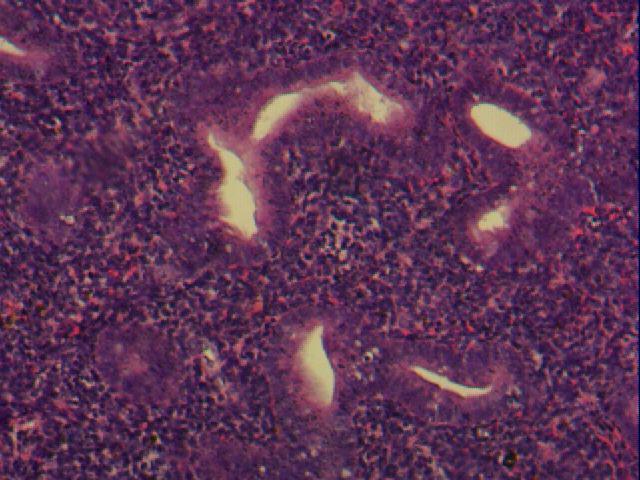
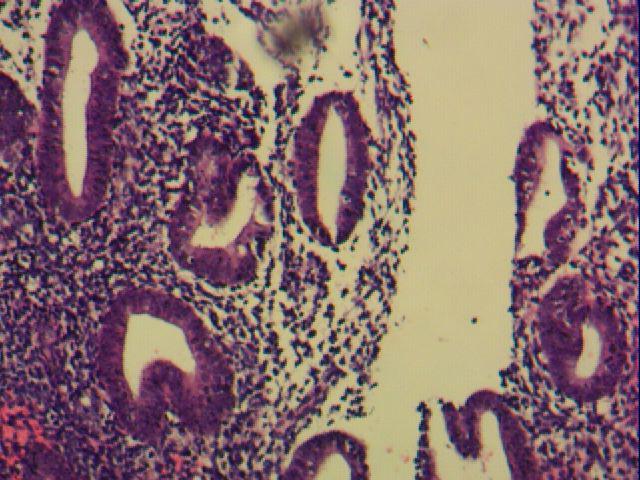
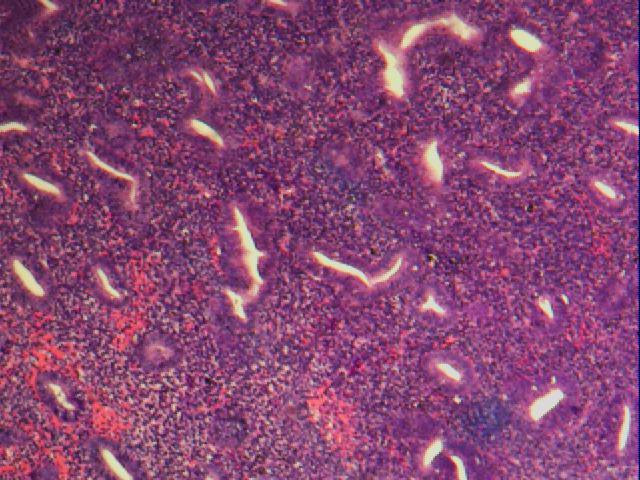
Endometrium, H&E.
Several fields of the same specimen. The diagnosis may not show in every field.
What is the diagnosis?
Proliferative-phase endometrium.